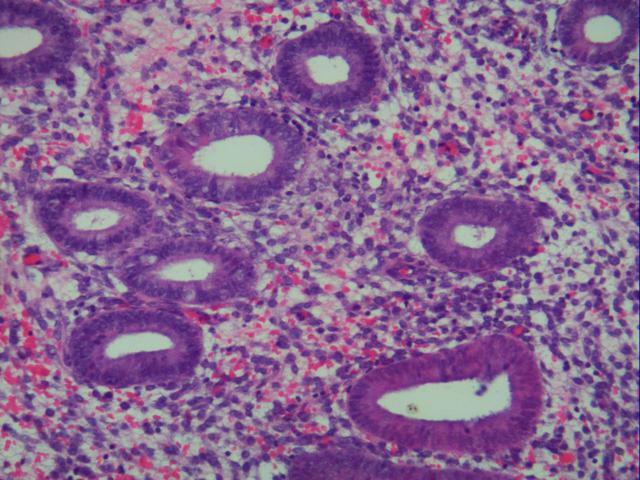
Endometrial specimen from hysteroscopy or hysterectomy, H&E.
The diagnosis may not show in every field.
Diagnosis: normal proliferative endometrium.